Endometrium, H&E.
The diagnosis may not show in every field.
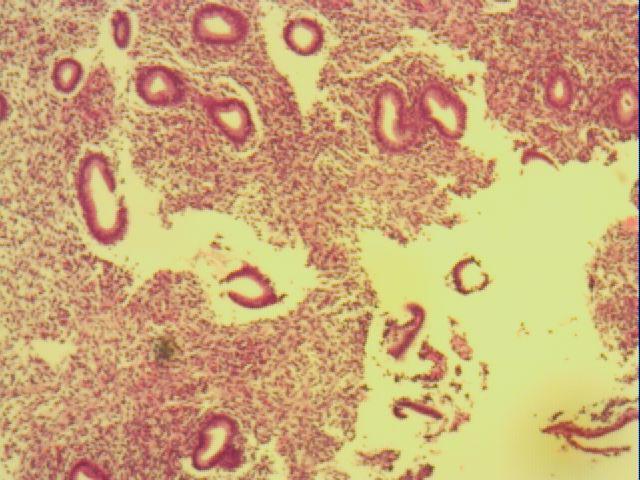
The findings are those of an endometrial polyp.